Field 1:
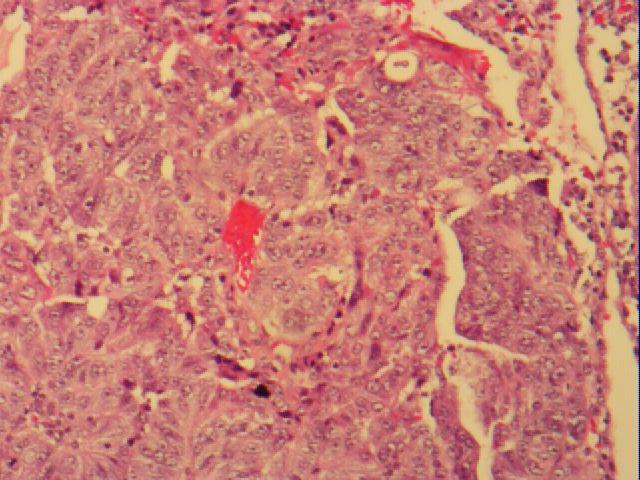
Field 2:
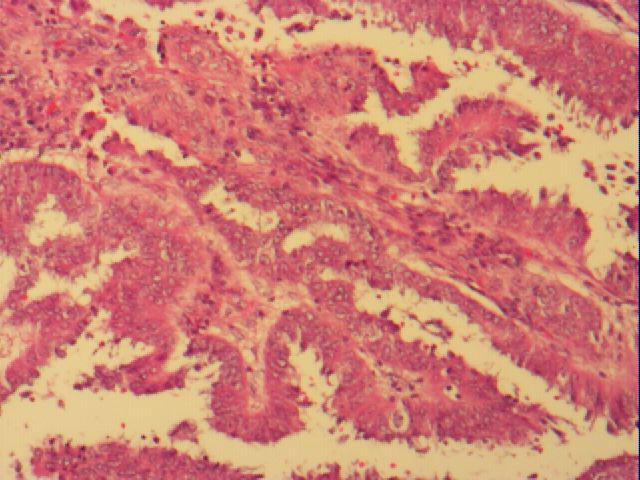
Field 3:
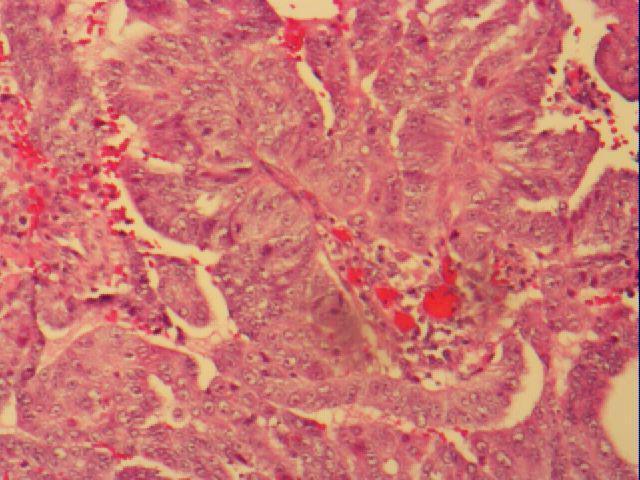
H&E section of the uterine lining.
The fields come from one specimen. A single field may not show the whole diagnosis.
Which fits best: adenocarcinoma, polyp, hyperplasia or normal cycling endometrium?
Adenocarcinoma.